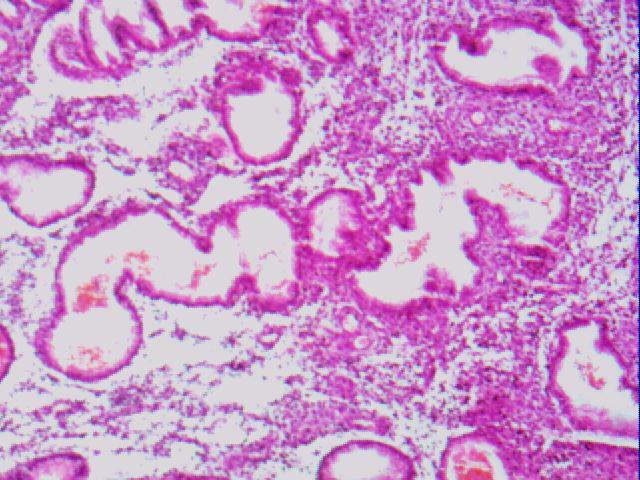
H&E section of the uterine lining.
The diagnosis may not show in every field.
The findings are those of normal endometrium, secretory (luteal) phase.